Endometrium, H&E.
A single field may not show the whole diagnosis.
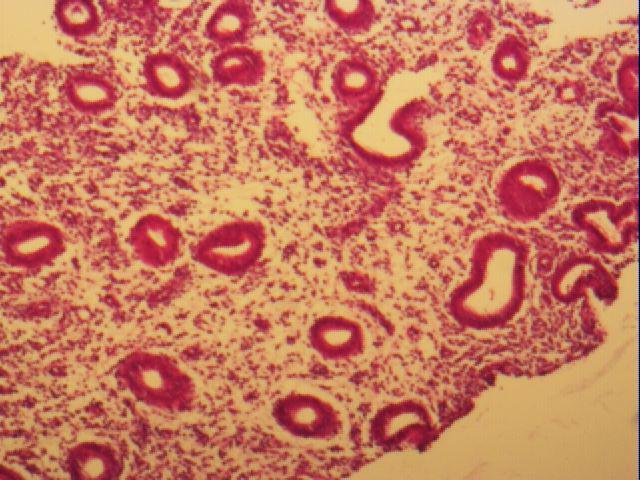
Diagnosis: normal proliferative endometrium.